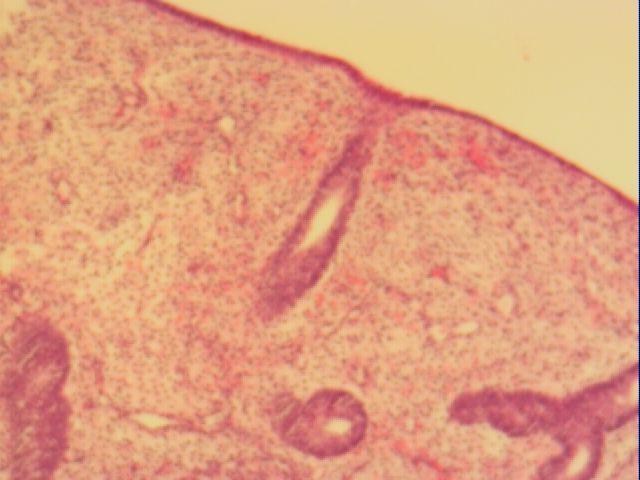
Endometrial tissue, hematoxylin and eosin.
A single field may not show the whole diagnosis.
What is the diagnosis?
Endometrial polyp.